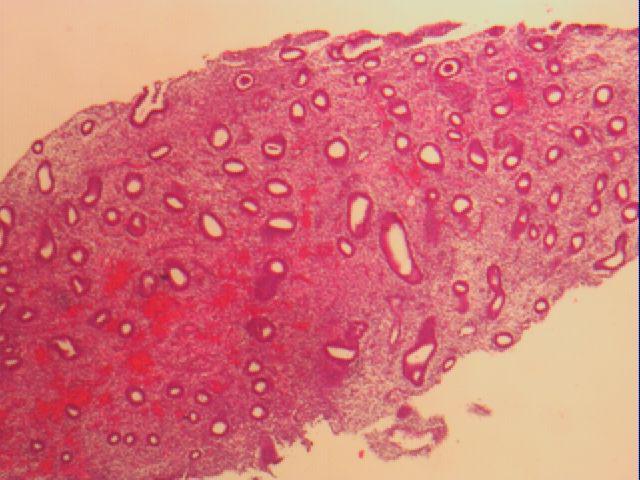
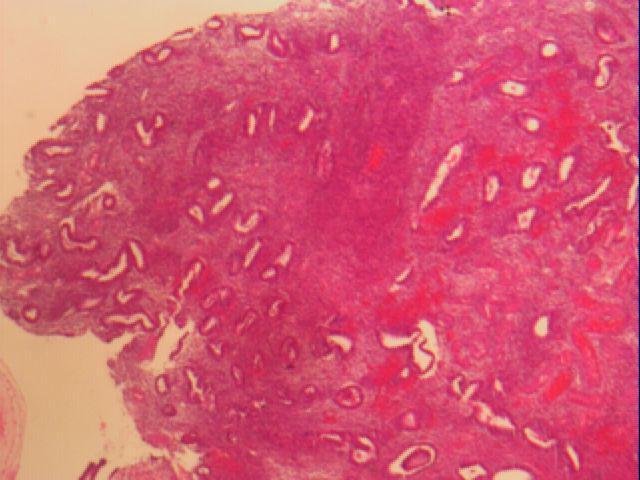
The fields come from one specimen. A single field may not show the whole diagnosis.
Endometrial specimen from hysteroscopy or hysterectomy, H&E.
Impression: benign endometrial polyp.